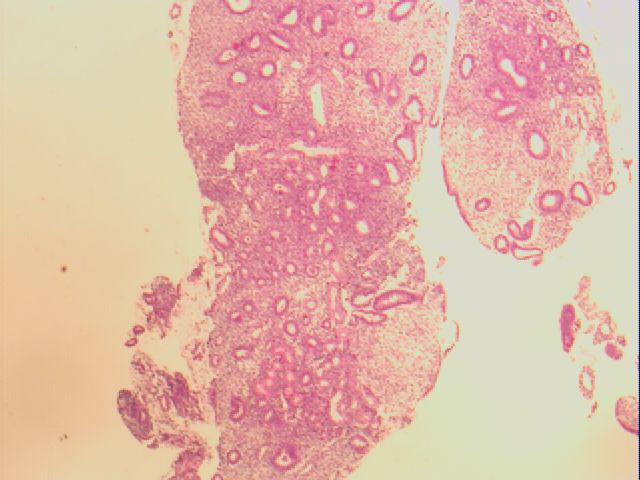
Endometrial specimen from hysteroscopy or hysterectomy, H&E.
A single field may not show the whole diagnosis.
Diagnosis: benign endometrial polyp.